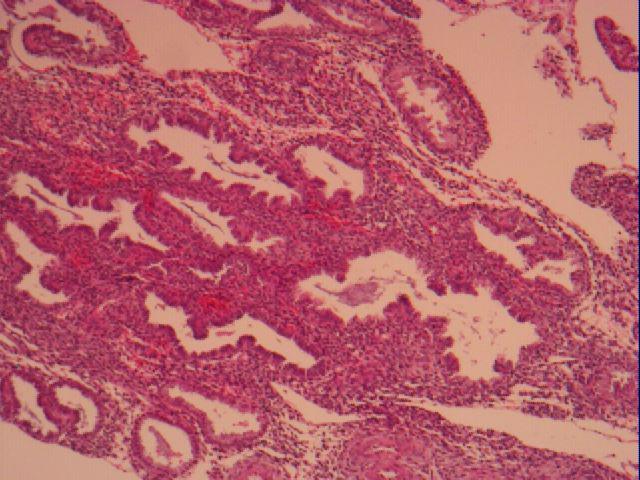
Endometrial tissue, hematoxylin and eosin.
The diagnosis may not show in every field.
Diagnosis: secretory-phase endometrium.